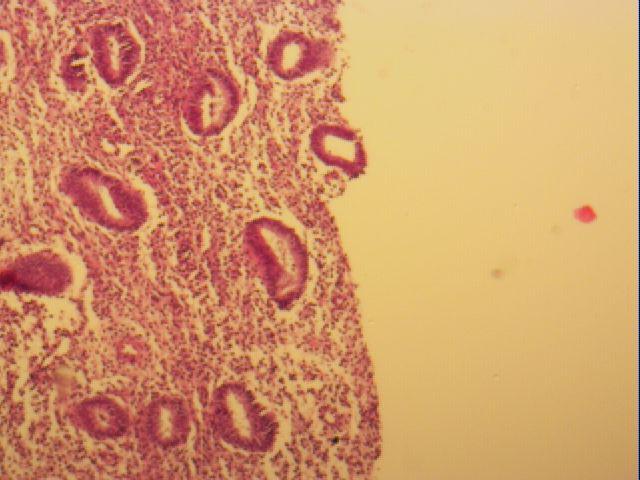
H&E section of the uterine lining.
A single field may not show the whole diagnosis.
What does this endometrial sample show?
Normal endometrium, proliferative (follicular) phase.